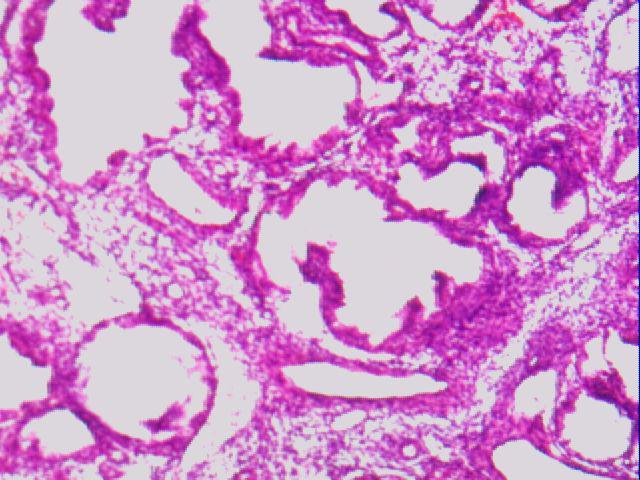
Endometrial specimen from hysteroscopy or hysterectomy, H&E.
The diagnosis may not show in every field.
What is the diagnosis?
Normal endometrium, secretory (luteal) phase.